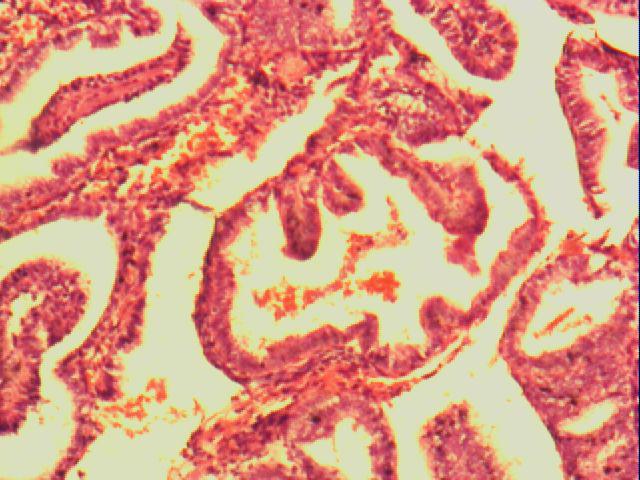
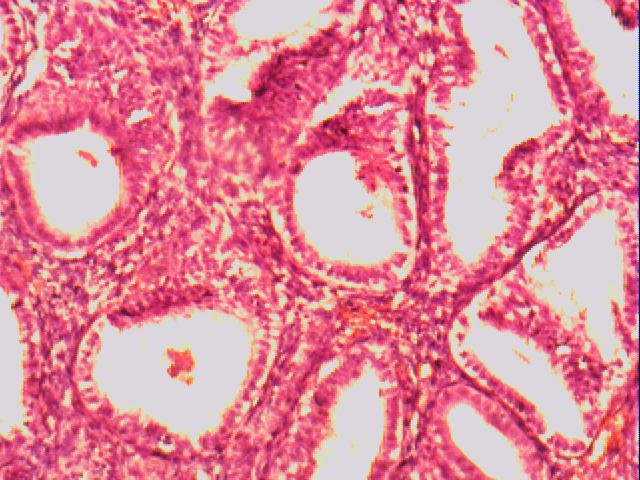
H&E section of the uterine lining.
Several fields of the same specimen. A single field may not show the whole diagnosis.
Impression: secretory-phase endometrium.